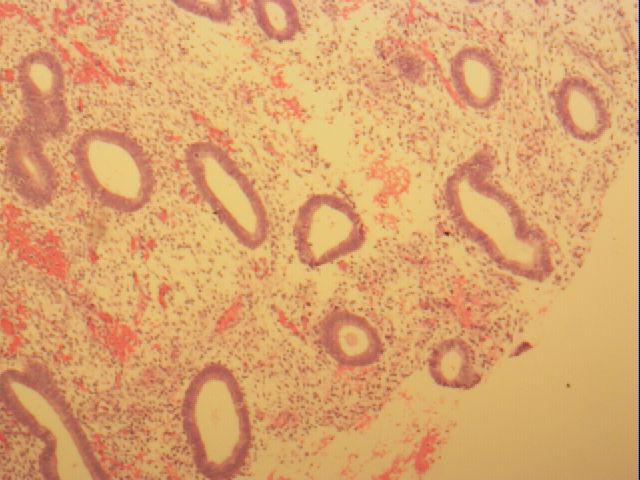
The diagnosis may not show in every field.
H&E section of the uterine lining.
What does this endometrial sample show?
Proliferative-phase endometrium.